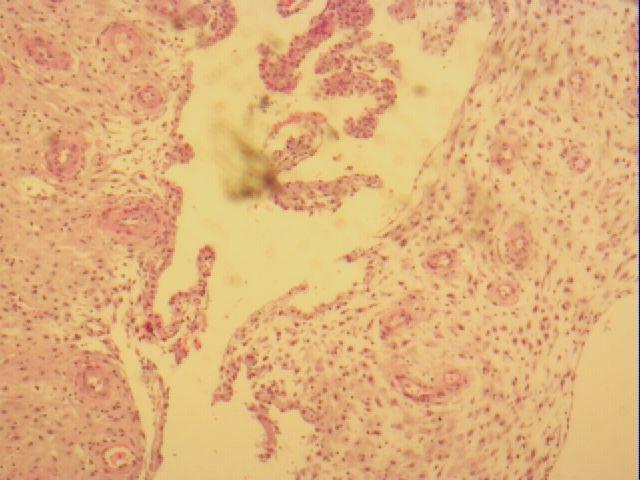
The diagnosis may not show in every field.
Endometrial specimen from hysteroscopy or hysterectomy, H&E.
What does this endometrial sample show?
Secretory-phase endometrium.